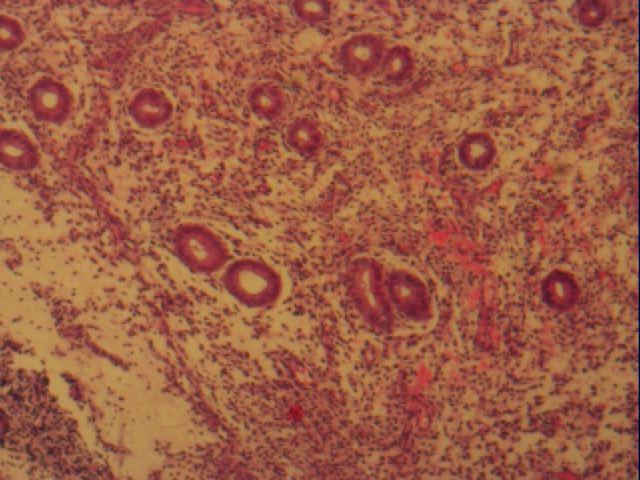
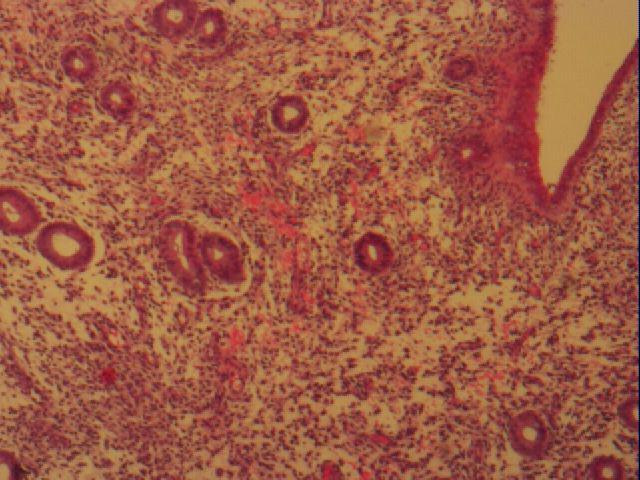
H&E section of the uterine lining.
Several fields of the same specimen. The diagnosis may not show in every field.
Diagnosis: normal endometrium, proliferative (follicular) phase.